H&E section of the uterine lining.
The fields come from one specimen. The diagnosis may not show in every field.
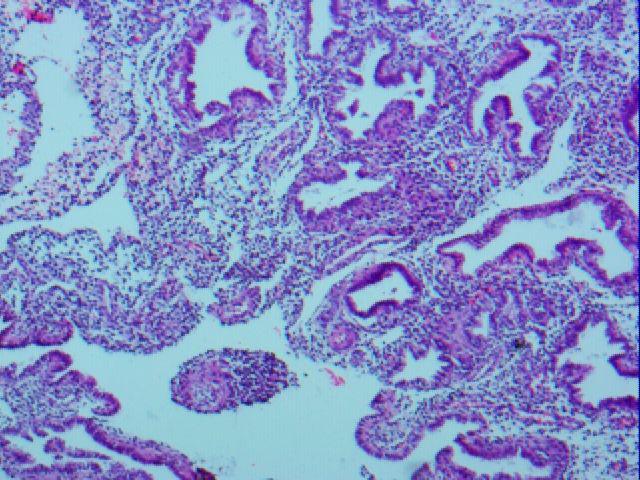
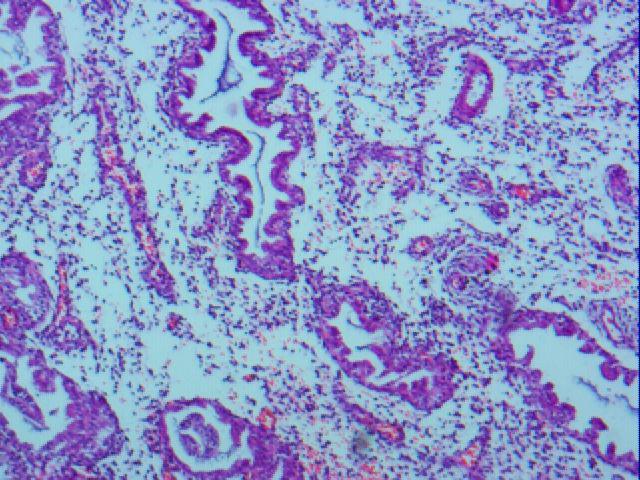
Appearances are of normal secretory endometrium.